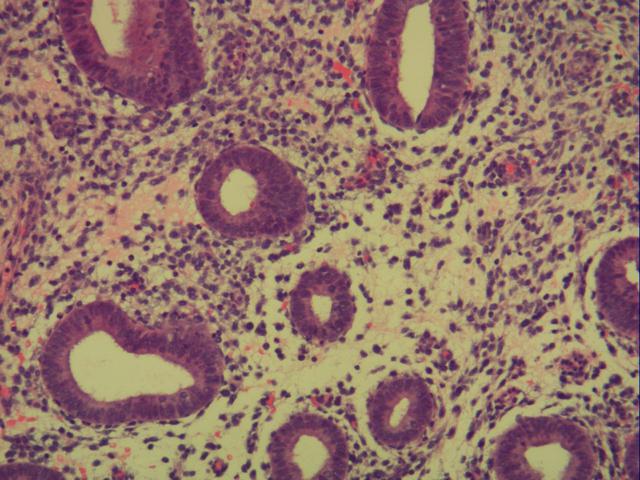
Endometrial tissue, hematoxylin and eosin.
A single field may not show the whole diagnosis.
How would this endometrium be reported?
Proliferative-phase endometrium.